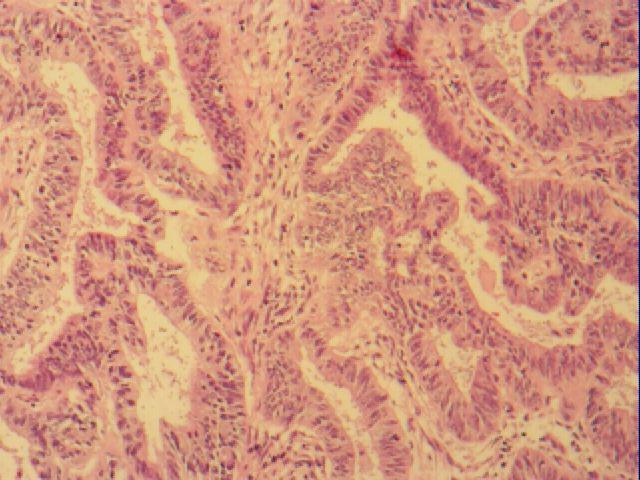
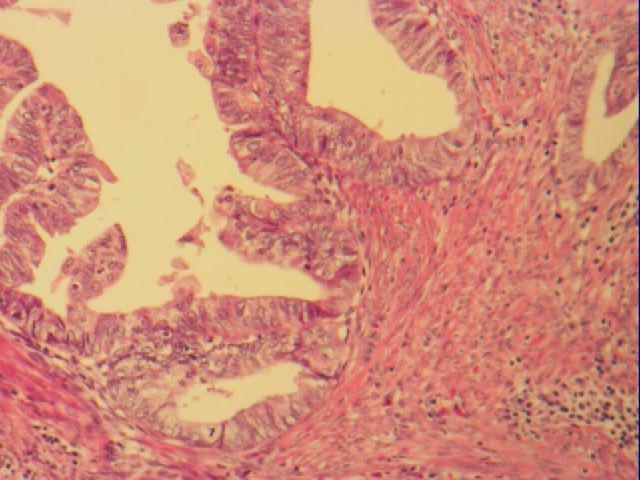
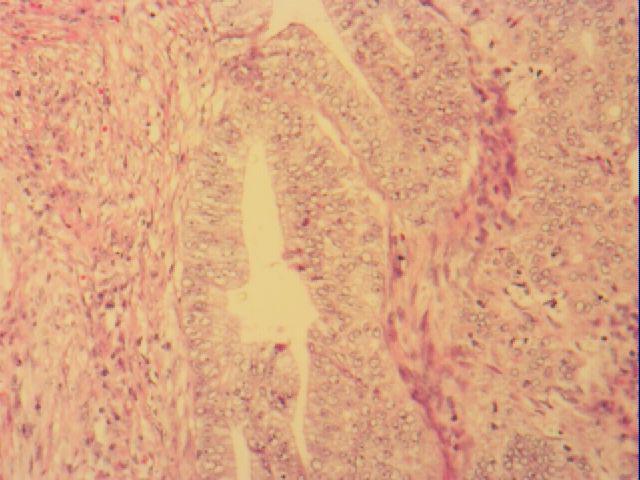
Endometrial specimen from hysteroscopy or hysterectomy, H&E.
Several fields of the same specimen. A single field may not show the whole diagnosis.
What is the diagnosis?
Adenocarcinoma of the endometrium.